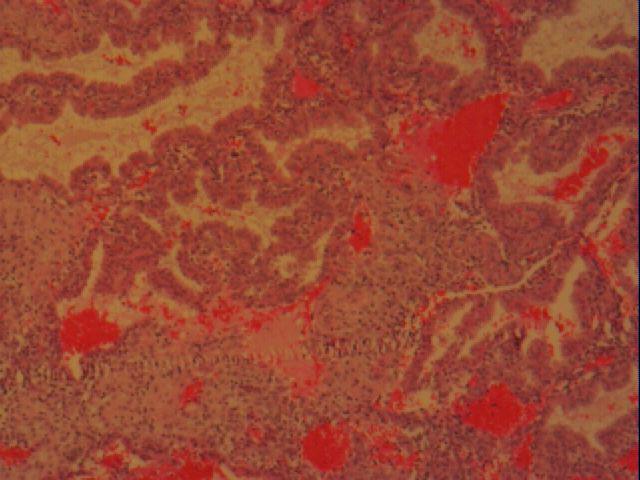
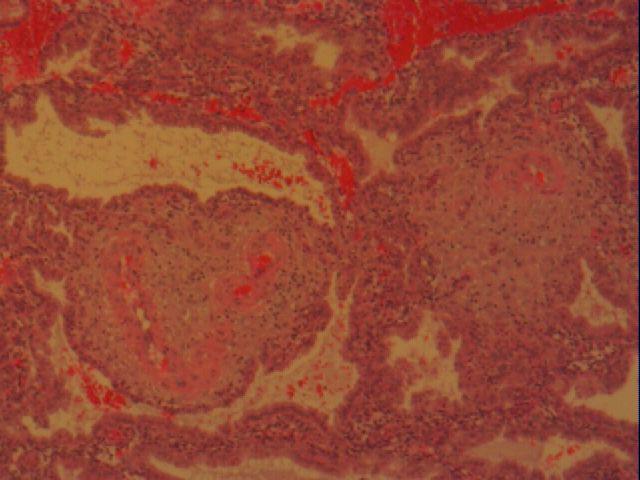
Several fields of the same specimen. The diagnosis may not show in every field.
Endometrium, H&E.
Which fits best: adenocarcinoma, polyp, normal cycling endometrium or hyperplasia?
Normal cycling endometrium.
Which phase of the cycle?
Secretory.